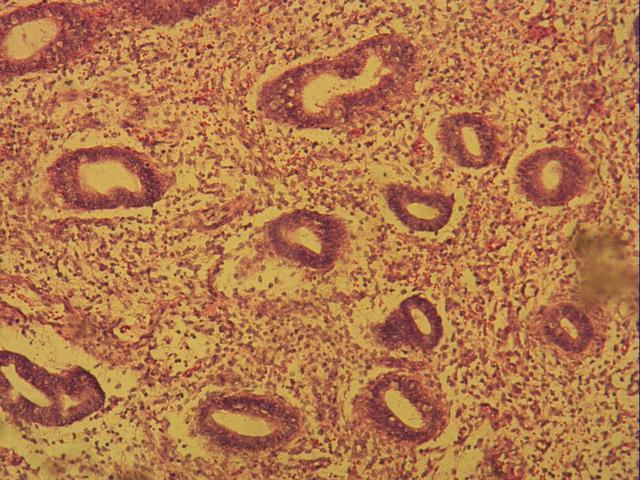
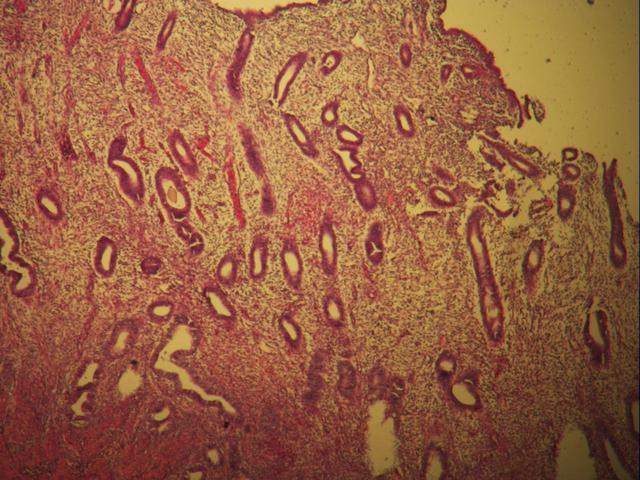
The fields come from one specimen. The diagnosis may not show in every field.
H&E section of the uterine lining.
The findings are those of normal endometrium, proliferative (follicular) phase.